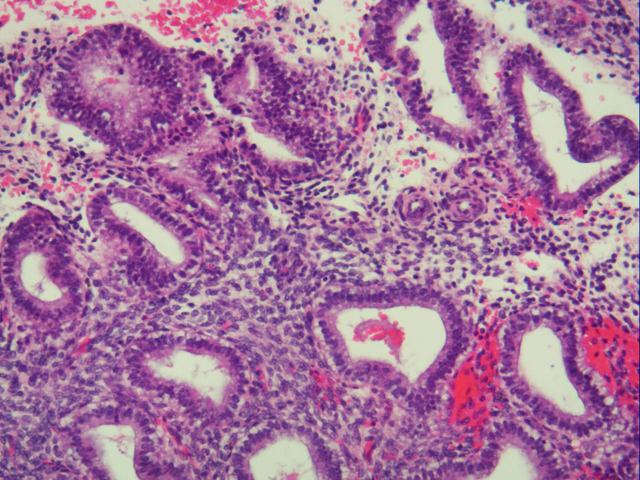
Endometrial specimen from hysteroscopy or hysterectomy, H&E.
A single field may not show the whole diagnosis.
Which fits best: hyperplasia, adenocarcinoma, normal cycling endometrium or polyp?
Normal cycling endometrium.
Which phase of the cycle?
Secretory.